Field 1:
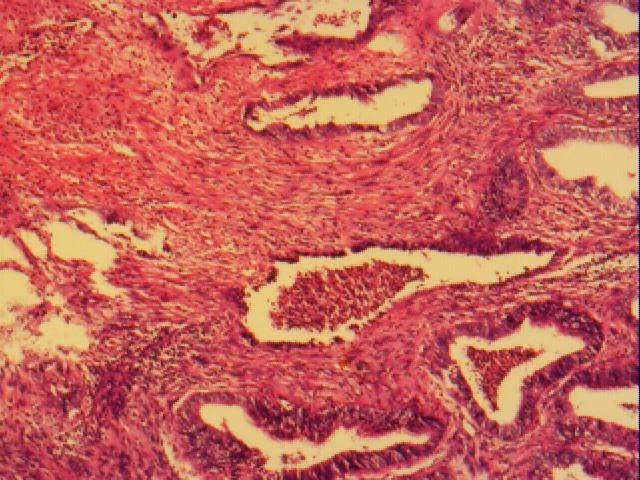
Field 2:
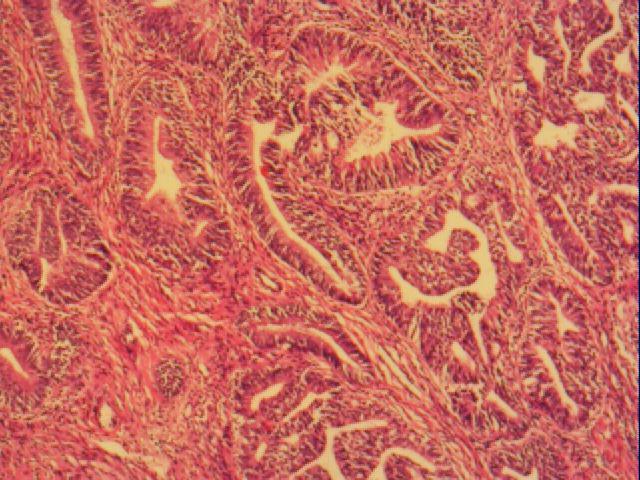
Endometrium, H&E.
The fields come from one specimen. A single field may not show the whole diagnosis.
Impression: adenocarcinoma of the endometrium.